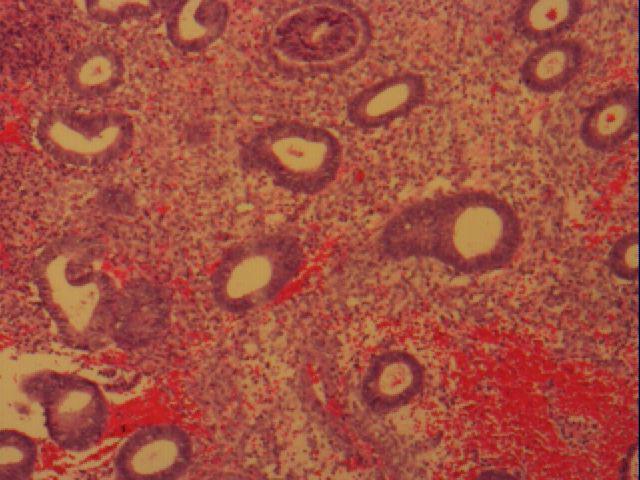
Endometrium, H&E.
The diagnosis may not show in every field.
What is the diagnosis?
Proliferative-phase endometrium.